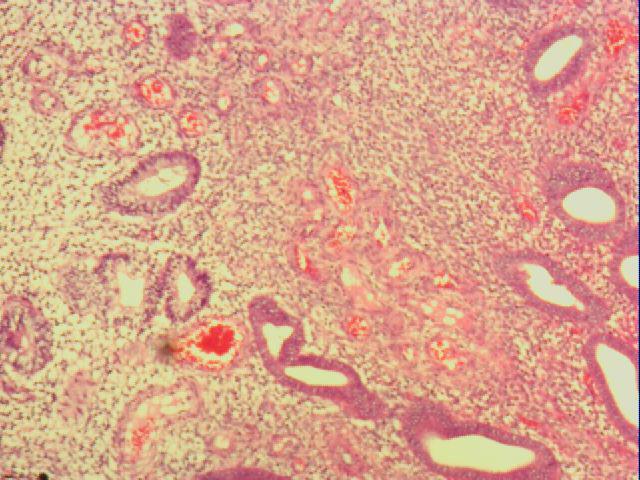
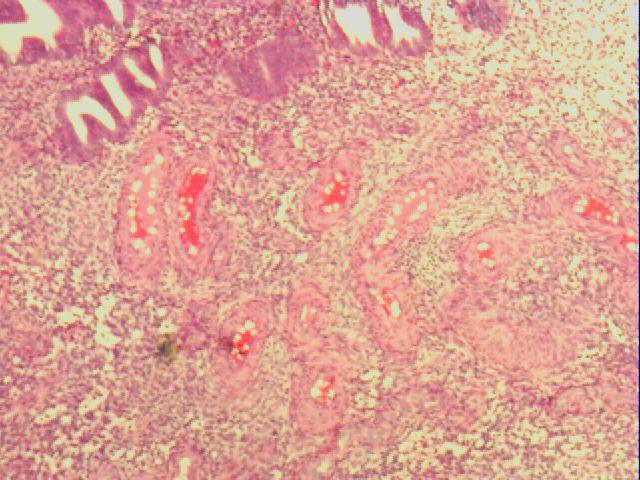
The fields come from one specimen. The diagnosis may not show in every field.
Endometrial tissue, hematoxylin and eosin.
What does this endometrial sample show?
Benign endometrial polyp.